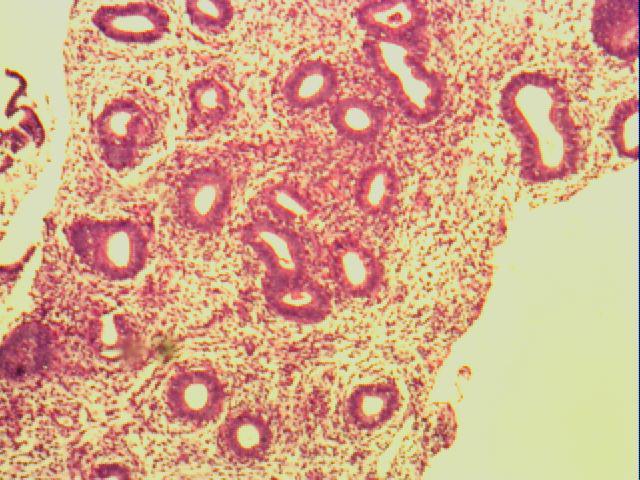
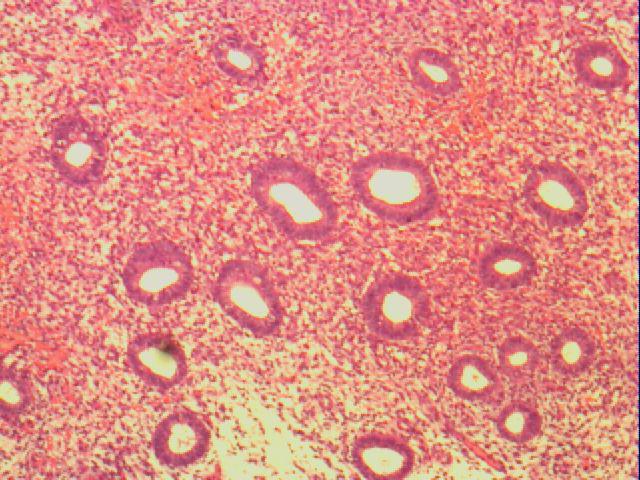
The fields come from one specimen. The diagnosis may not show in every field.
Endometrium, H&E.
The findings are those of an endometrial polyp.